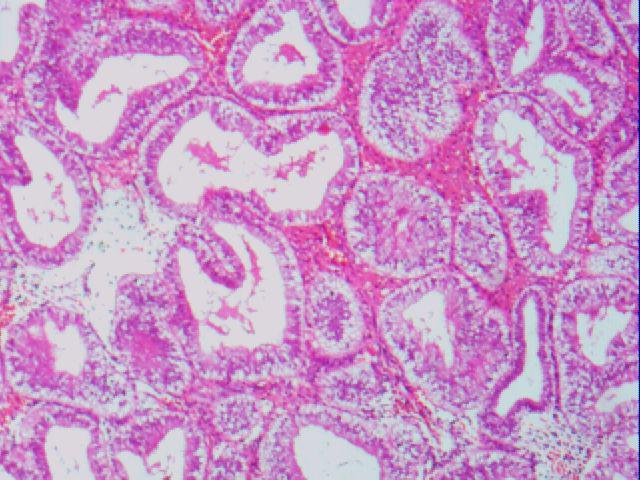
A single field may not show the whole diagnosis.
H&E section of the uterine lining.
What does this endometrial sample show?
Secretory-phase endometrium.